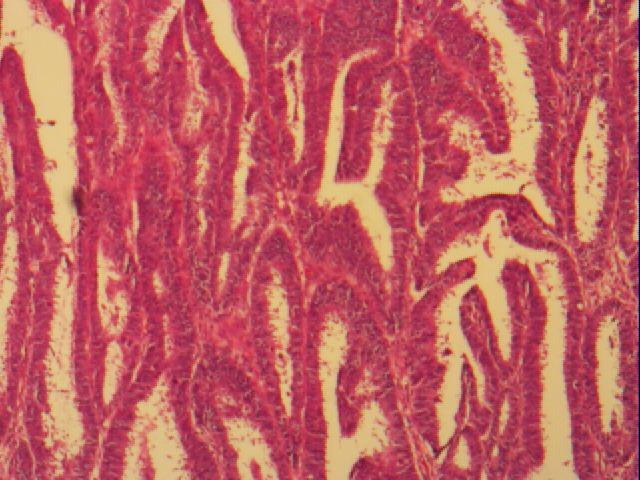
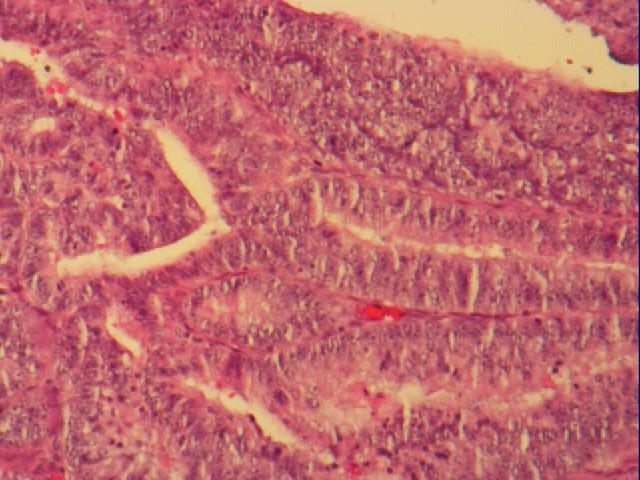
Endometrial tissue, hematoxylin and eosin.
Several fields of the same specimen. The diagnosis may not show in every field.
Impression: endometrial adenocarcinoma.